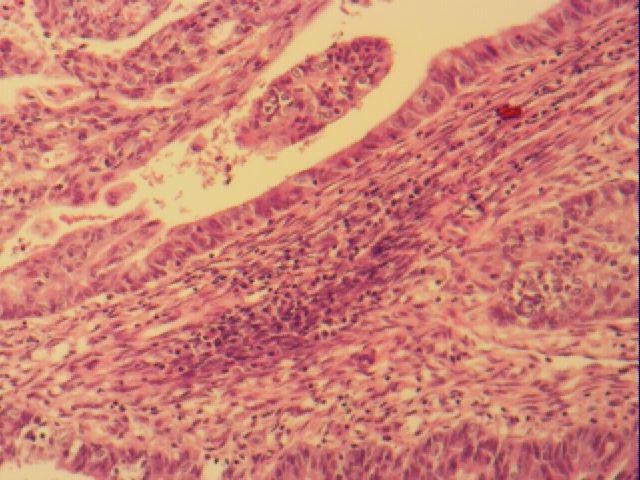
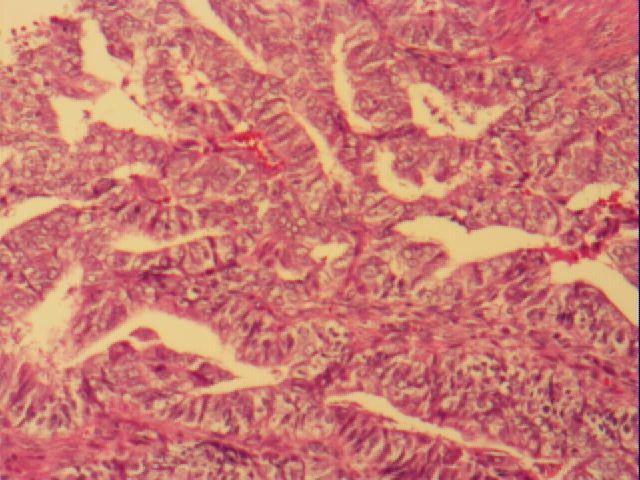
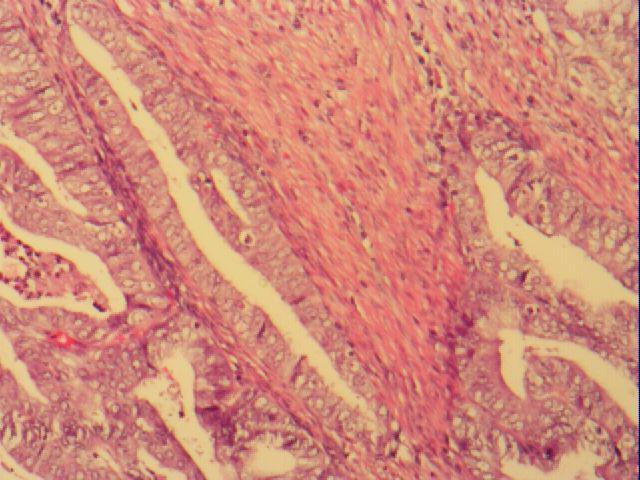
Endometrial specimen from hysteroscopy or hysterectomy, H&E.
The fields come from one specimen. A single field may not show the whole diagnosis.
The findings are those of adenocarcinoma of the endometrium.